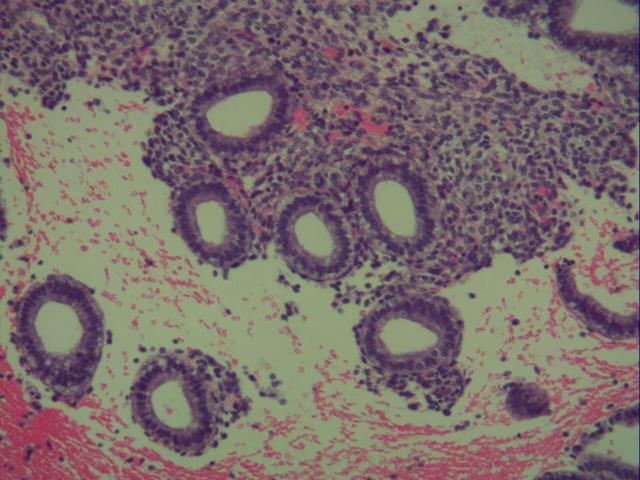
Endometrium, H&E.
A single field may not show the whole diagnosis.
Impression: secretory-phase endometrium.